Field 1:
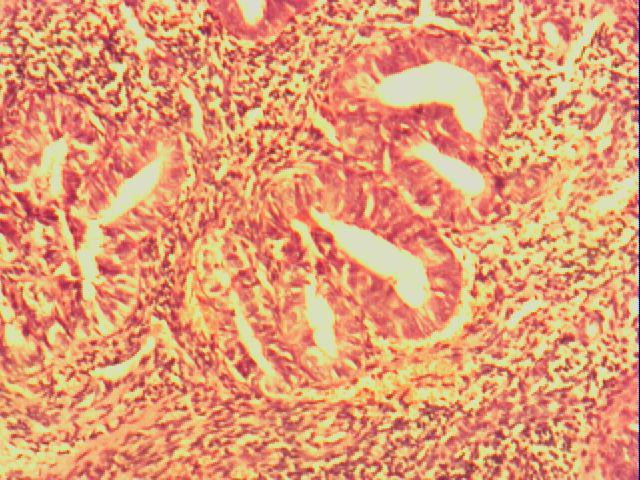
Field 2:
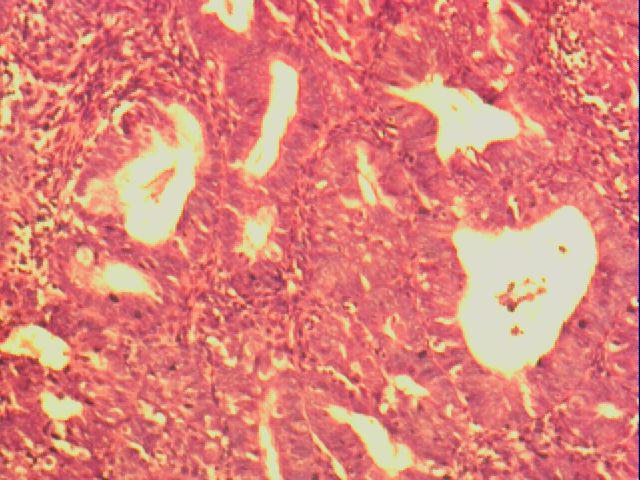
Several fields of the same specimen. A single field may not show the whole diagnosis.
Endometrial specimen from hysteroscopy or hysterectomy, H&E.
Impression: endometrial hyperplasia, complex pattern.